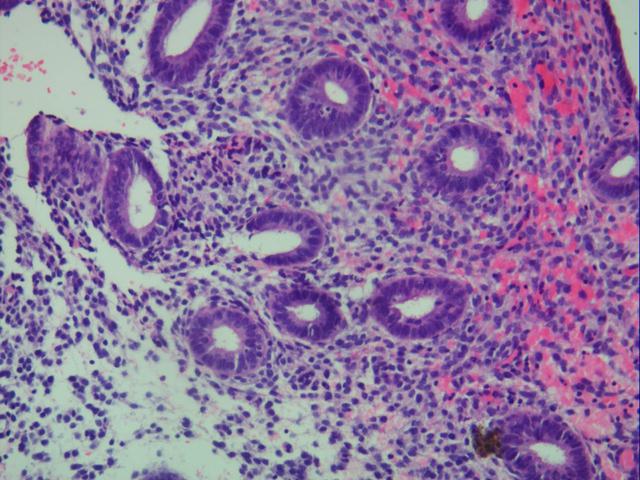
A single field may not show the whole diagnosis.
Endometrial specimen from hysteroscopy or hysterectomy, H&E.
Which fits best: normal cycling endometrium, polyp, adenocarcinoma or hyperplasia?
Normal cycling endometrium.
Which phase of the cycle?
Proliferative.